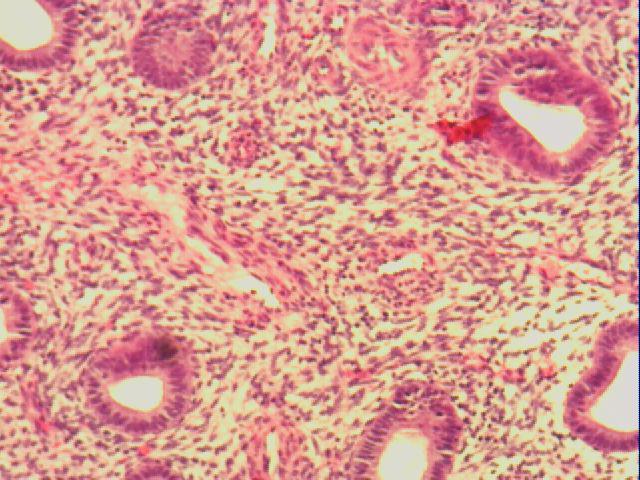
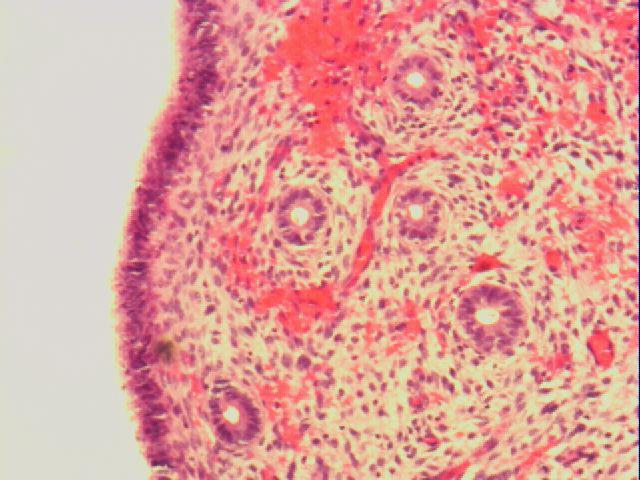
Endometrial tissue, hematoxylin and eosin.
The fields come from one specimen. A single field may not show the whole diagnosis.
Impression: benign endometrial polyp.